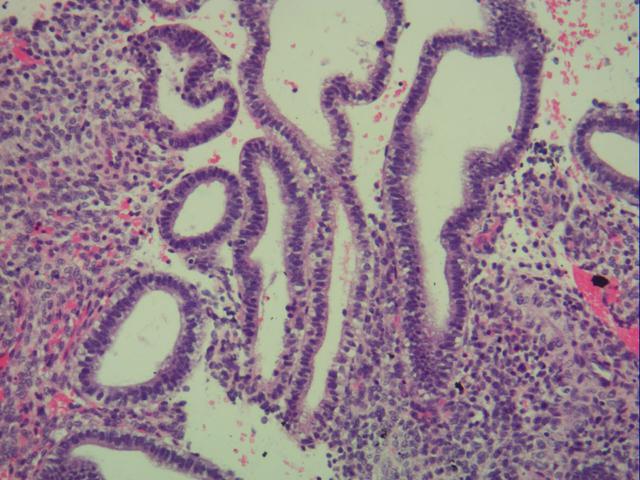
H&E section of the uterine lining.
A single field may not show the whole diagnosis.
Appearances are of normal secretory endometrium.